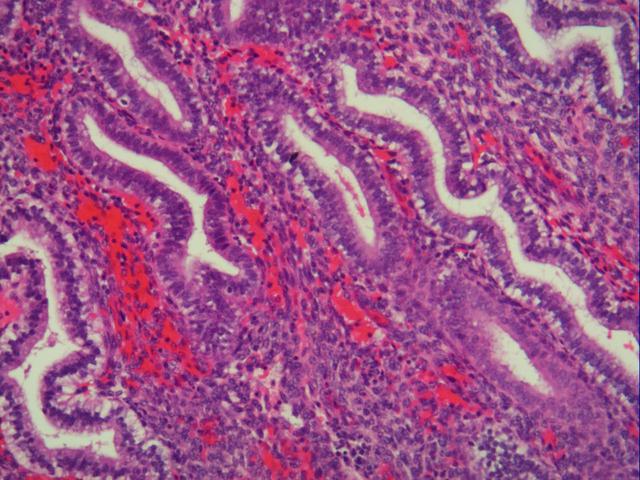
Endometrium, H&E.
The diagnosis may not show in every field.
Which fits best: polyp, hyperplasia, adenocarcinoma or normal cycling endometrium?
Normal cycling endometrium.
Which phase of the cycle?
Secretory.